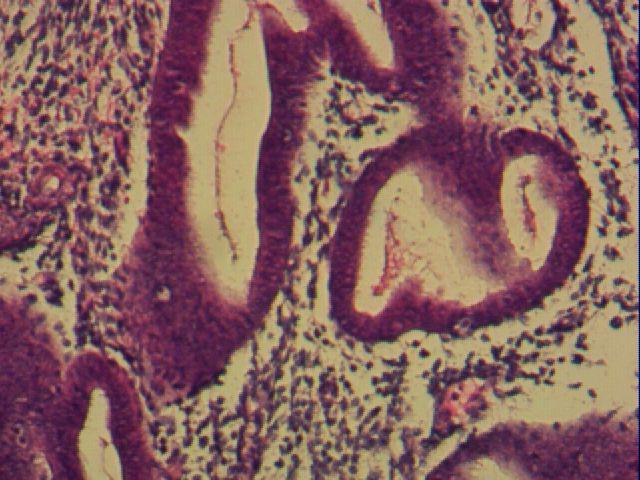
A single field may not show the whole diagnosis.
H&E section of the uterine lining.
Diagnosis: normal endometrium, proliferative (follicular) phase.